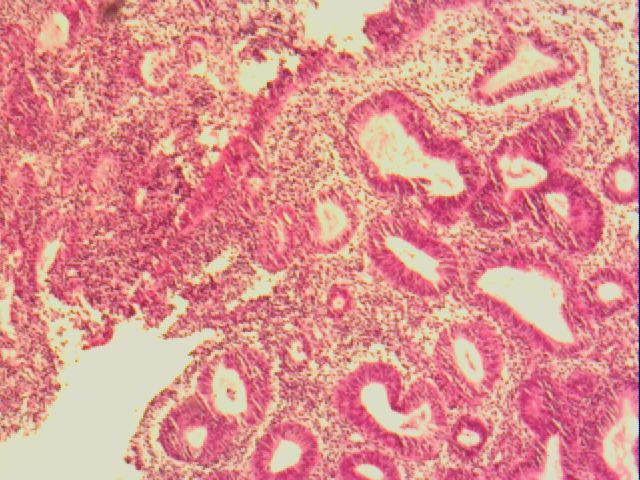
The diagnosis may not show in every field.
Endometrium, H&E.
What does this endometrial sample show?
Proliferative-phase endometrium.